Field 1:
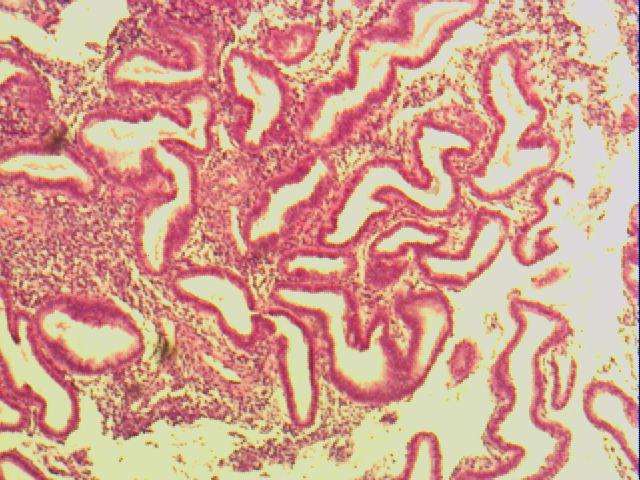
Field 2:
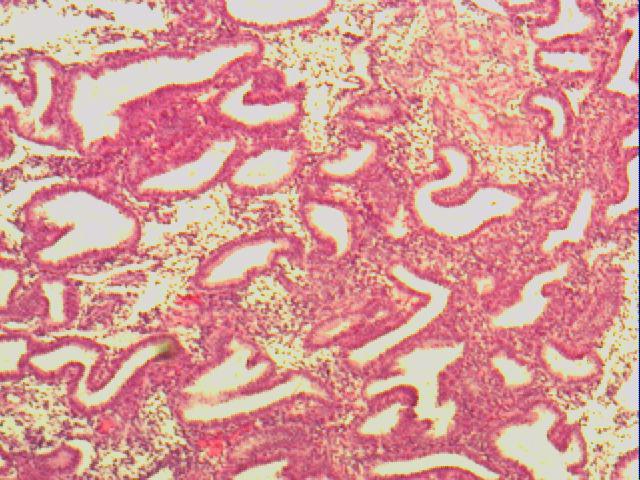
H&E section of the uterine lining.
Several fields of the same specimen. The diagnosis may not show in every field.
The tissue shows an endometrial polyp.